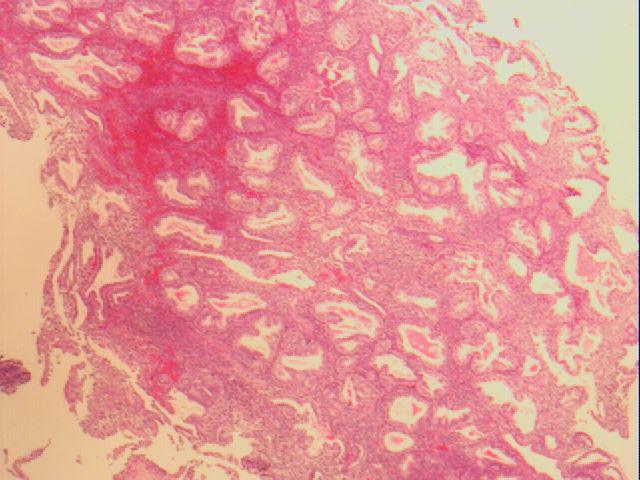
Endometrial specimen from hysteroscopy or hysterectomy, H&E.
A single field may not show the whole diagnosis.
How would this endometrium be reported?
Secretory-phase endometrium.